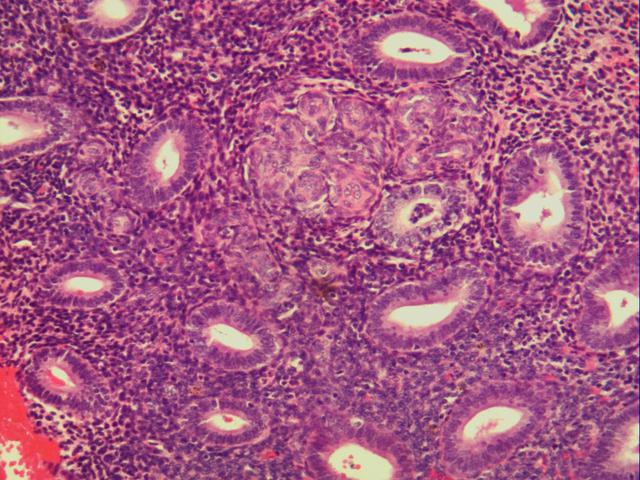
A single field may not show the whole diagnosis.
Endometrial tissue, hematoxylin and eosin.
Impression: benign endometrial polyp.